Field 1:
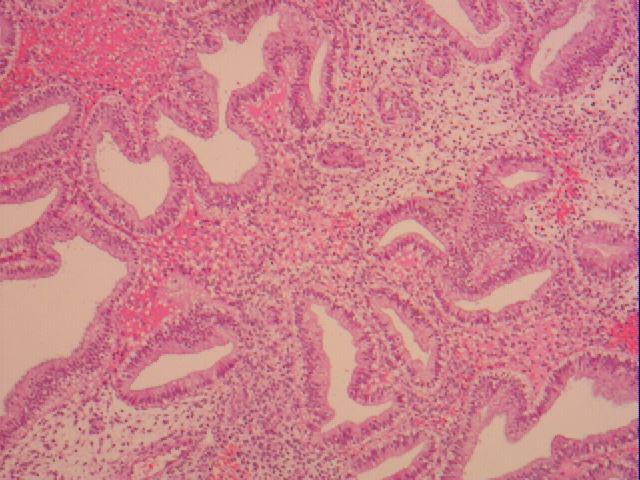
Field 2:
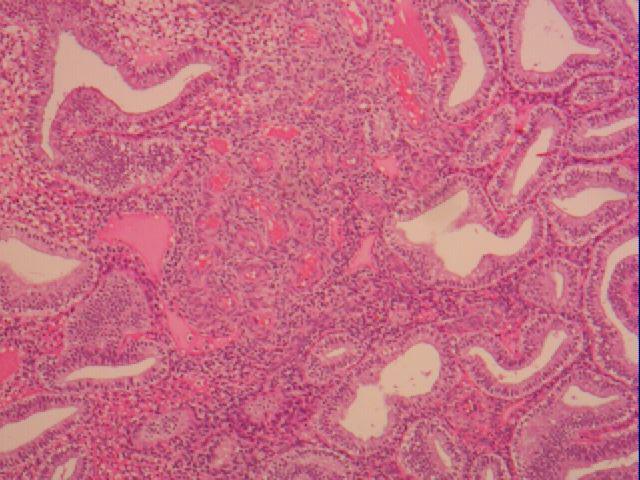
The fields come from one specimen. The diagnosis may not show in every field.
Endometrial tissue, hematoxylin and eosin.
Diagnosis: benign endometrial polyp.